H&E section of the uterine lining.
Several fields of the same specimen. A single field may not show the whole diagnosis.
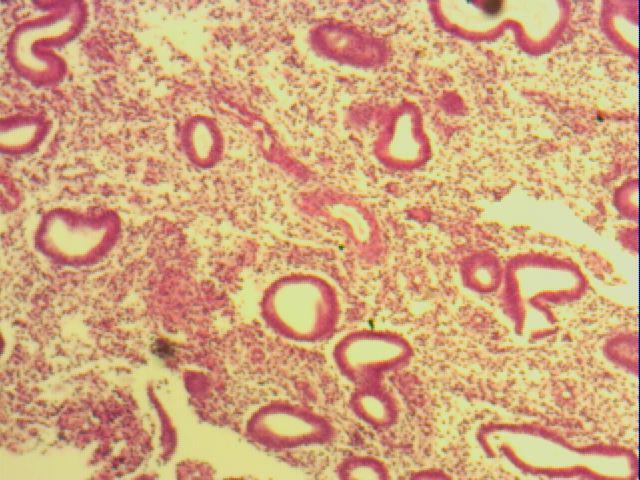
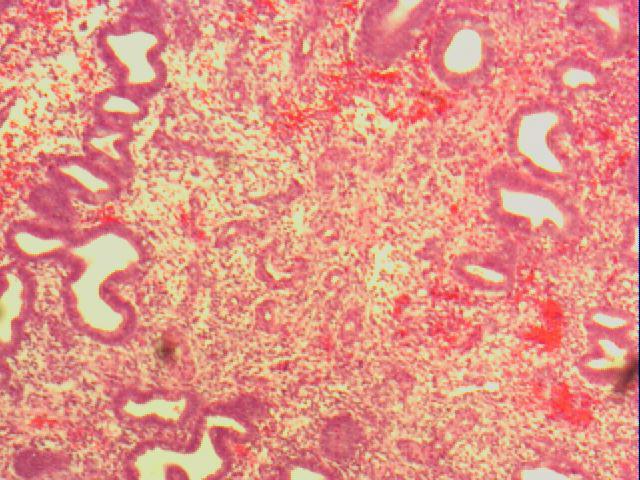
The findings are those of normal proliferative endometrium.